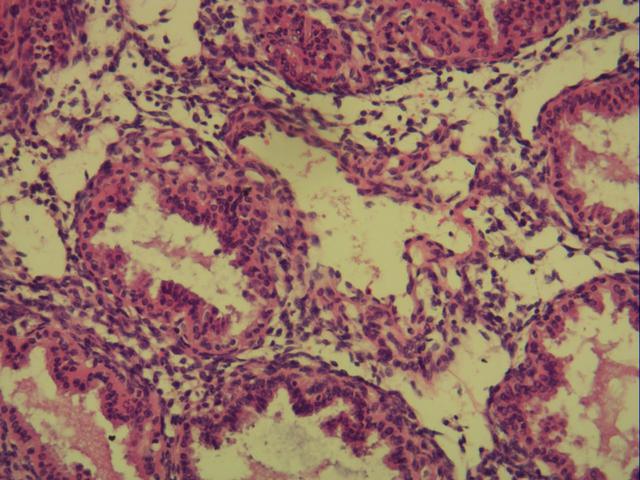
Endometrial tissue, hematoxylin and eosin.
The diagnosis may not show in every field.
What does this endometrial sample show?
Normal endometrium, secretory (luteal) phase.